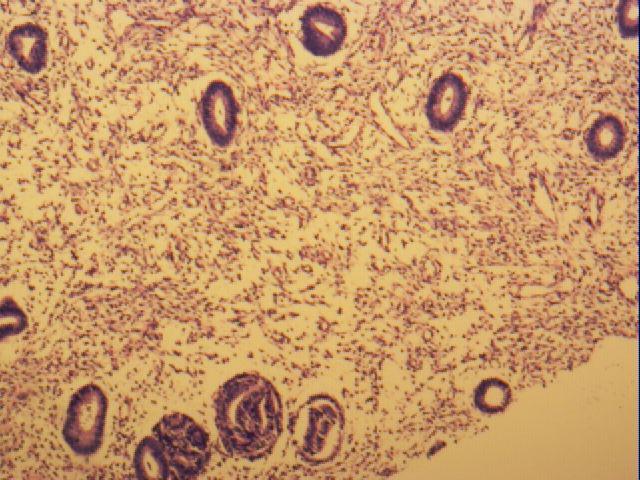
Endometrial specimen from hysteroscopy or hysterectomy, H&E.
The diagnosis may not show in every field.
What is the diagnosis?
Proliferative-phase endometrium.